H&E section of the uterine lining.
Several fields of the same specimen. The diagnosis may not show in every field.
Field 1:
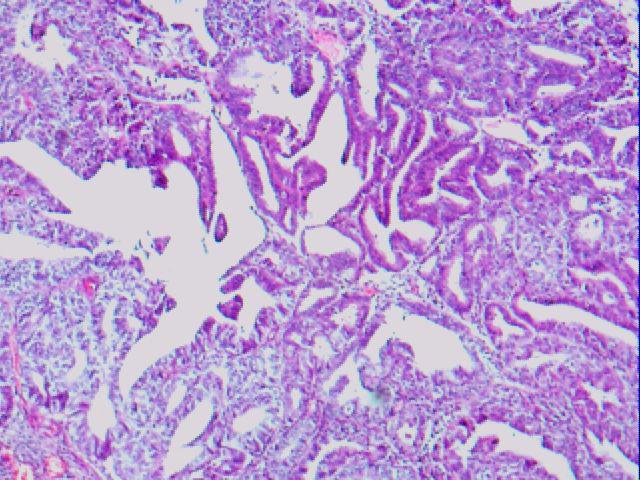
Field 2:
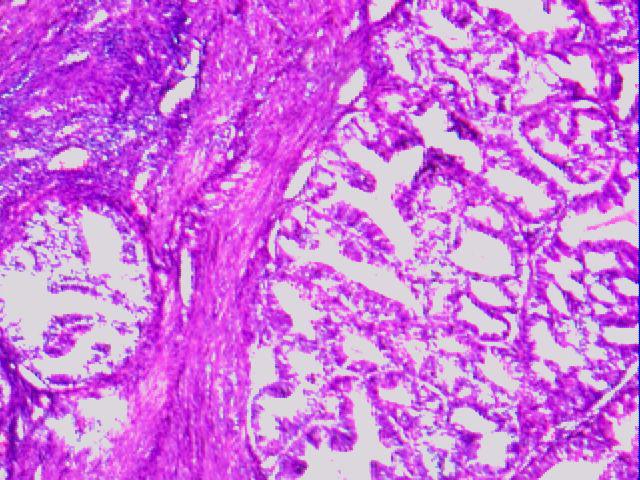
Diagnosis: endometrial adenocarcinoma.